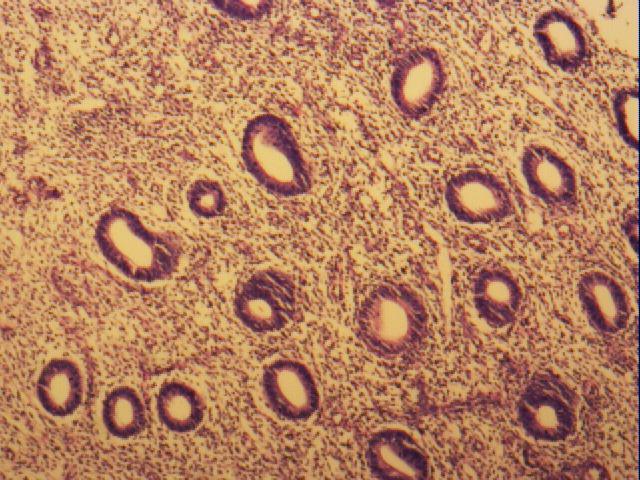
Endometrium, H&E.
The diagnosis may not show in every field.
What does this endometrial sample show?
Normal endometrium, proliferative (follicular) phase.